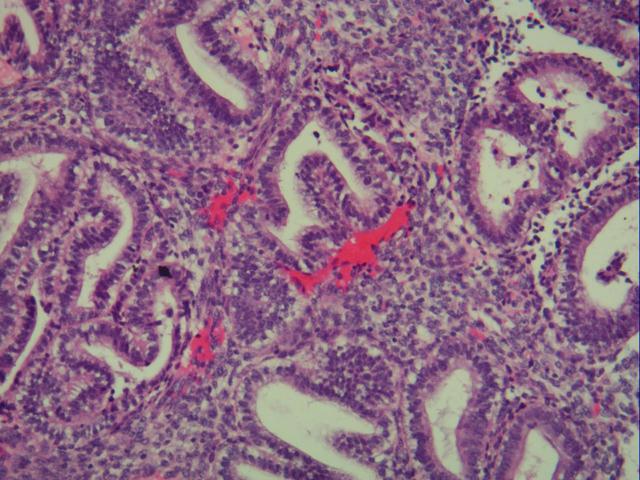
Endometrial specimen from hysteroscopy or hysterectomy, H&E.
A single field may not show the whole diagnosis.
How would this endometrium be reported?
Normal secretory endometrium.